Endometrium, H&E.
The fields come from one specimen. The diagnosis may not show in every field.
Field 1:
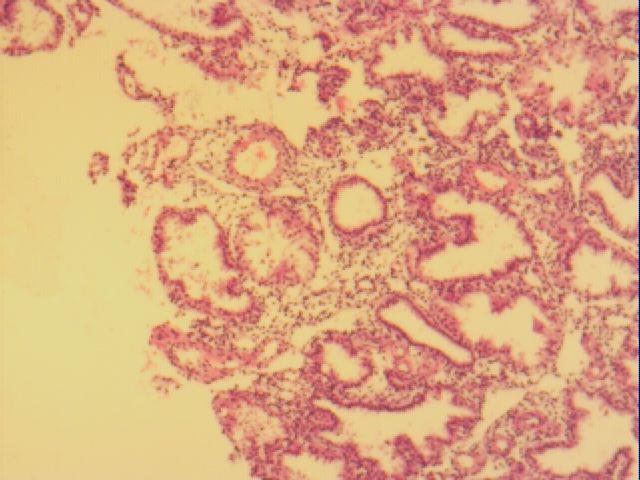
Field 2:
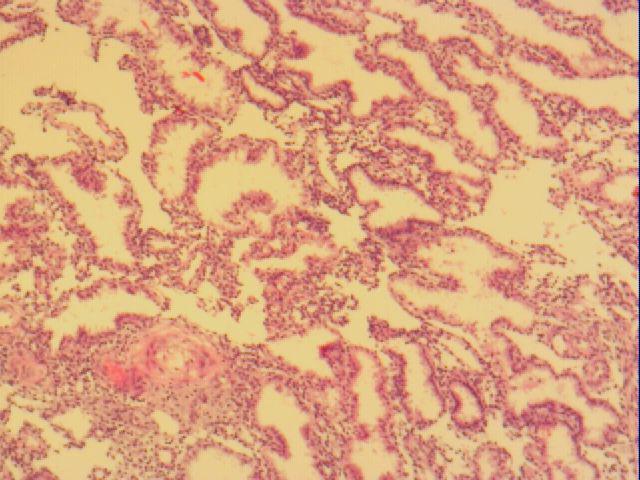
Appearances are of normal endometrium, secretory (luteal) phase.